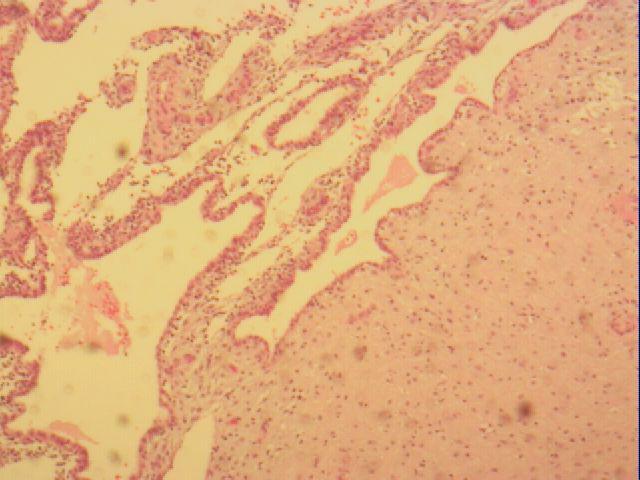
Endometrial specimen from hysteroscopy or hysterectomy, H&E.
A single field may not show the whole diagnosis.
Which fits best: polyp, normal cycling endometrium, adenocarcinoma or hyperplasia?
Normal cycling endometrium.
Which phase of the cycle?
Secretory.